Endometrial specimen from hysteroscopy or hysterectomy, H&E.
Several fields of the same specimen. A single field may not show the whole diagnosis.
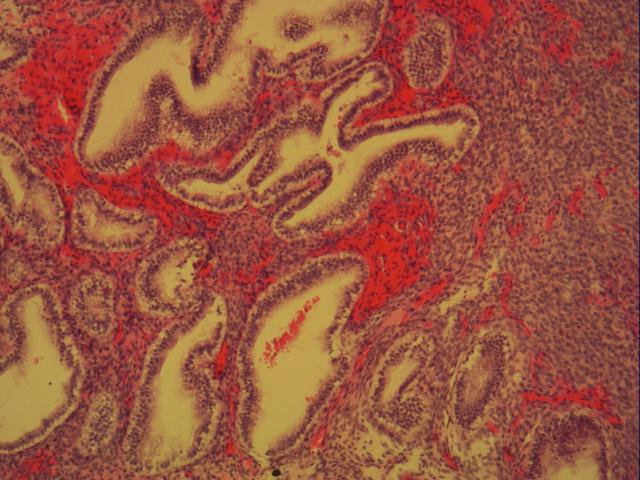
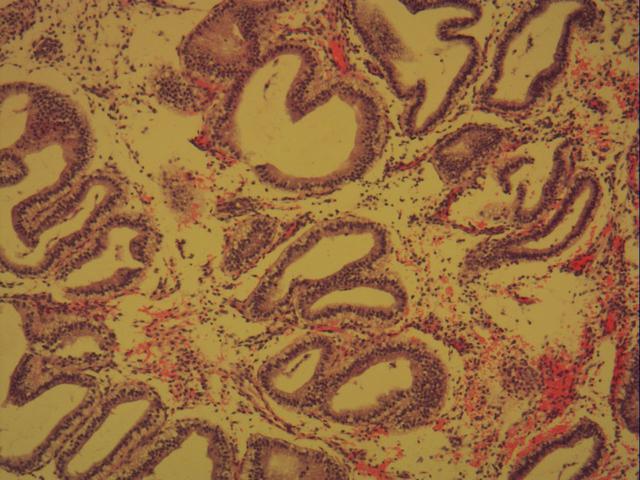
Impression: secretory-phase endometrium.